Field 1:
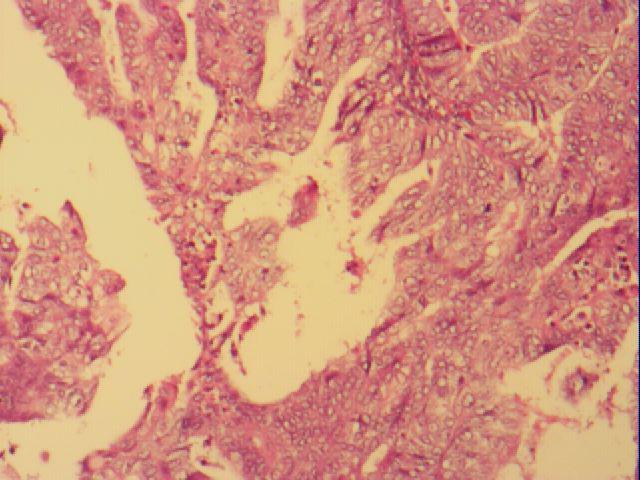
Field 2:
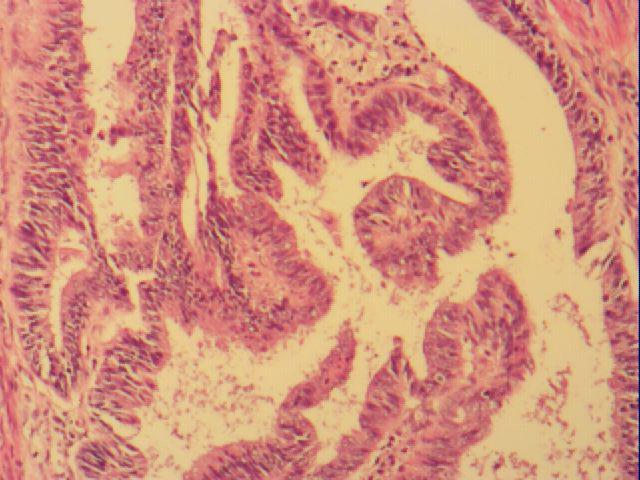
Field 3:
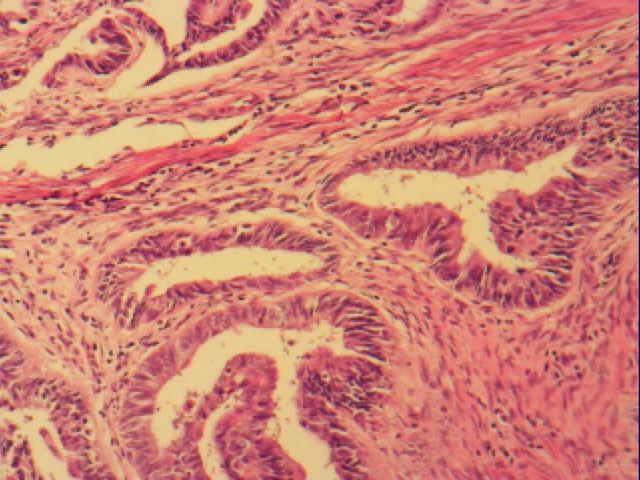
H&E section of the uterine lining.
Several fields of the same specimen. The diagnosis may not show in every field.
Diagnosis: adenocarcinoma of the endometrium.